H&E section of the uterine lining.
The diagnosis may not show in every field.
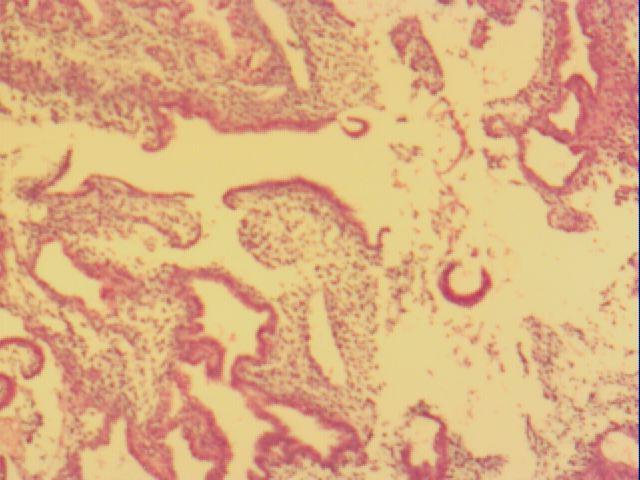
The tissue shows normal endometrium, secretory (luteal) phase.